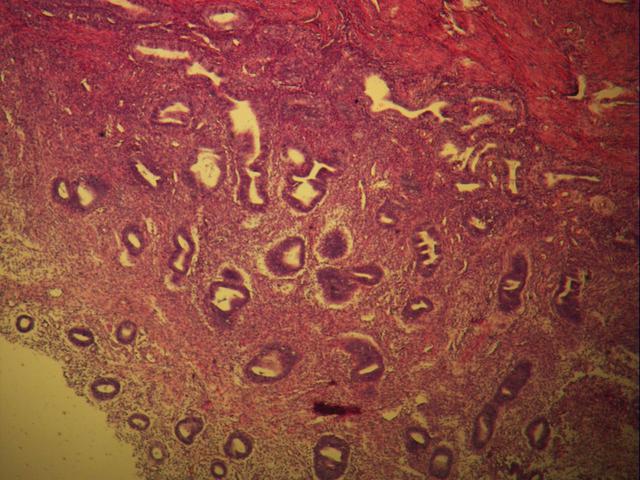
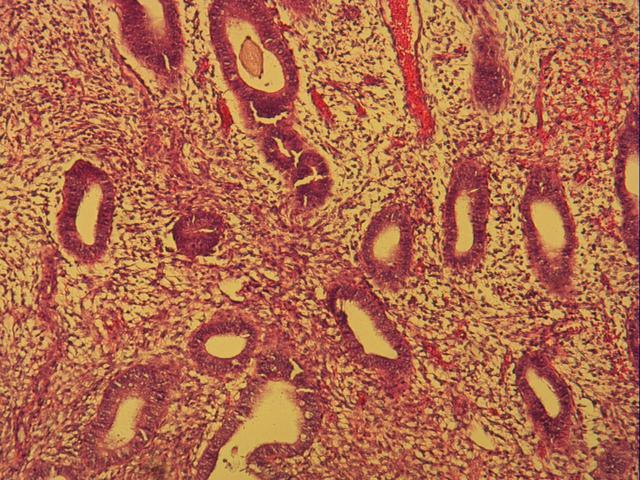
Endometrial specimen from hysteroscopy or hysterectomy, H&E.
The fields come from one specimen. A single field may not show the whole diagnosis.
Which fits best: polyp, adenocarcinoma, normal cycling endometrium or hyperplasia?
Normal cycling endometrium.
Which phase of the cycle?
Proliferative.